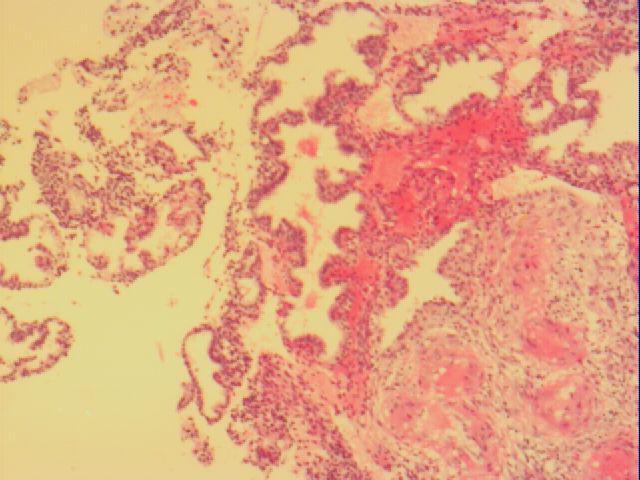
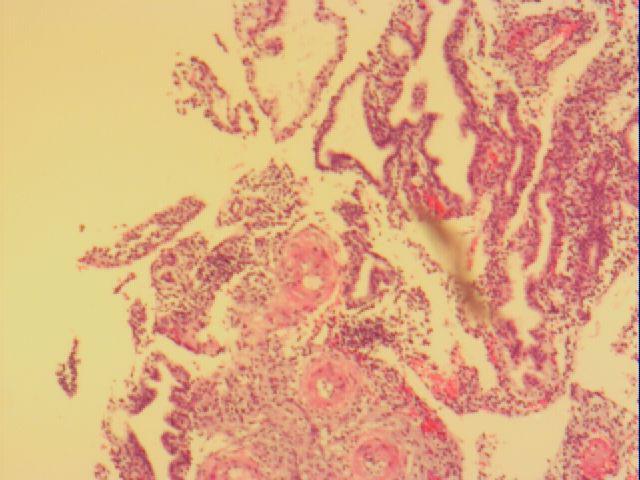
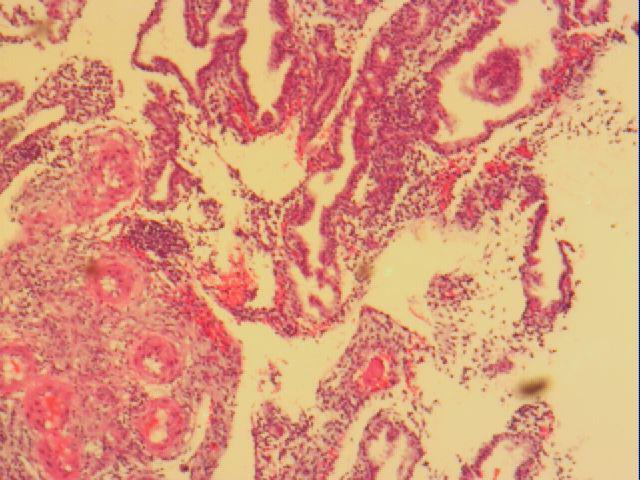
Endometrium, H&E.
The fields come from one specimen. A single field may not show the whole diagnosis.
The tissue shows secretory-phase endometrium.